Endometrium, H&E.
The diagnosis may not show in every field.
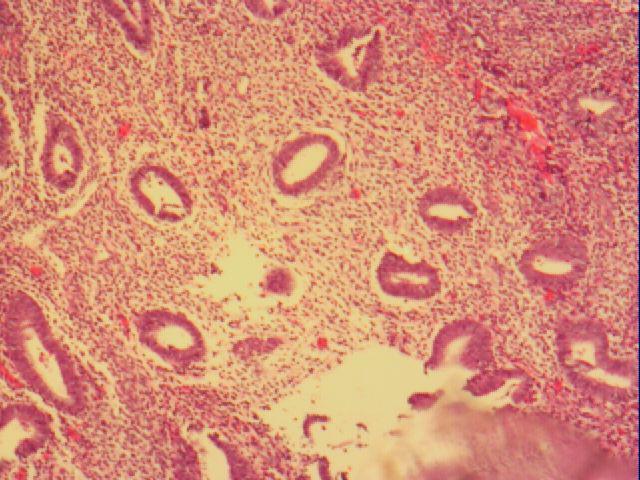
Impression: benign endometrial polyp.